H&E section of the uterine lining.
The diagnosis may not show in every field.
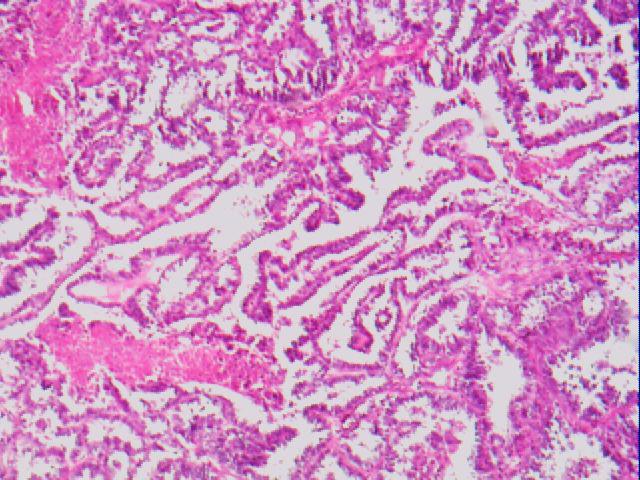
Appearances are of endometrial adenocarcinoma.